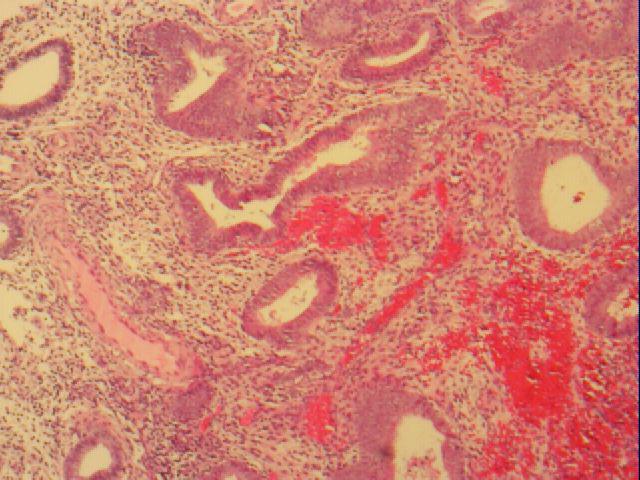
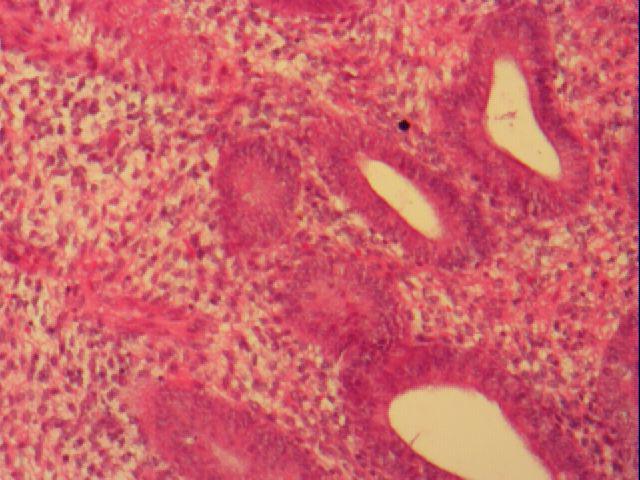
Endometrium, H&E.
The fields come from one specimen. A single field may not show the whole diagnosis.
Impression: benign endometrial polyp.